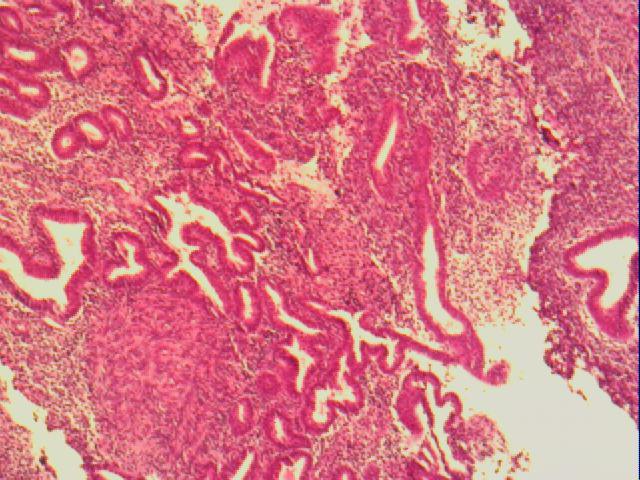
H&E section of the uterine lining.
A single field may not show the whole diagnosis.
Appearances are of normal endometrium, proliferative (follicular) phase.